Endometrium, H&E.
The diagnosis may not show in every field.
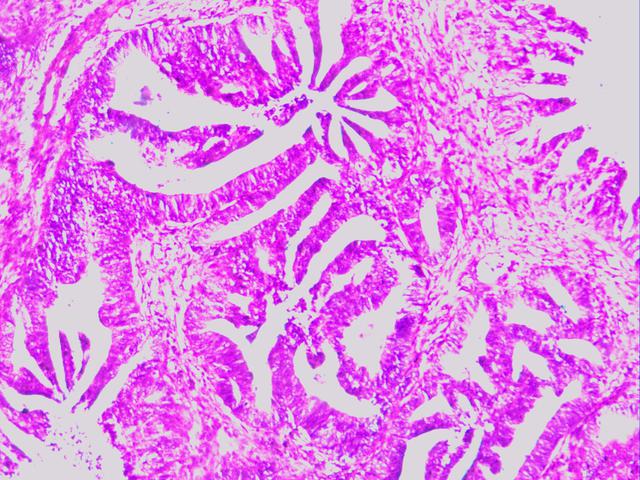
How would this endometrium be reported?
Endometrial adenocarcinoma.